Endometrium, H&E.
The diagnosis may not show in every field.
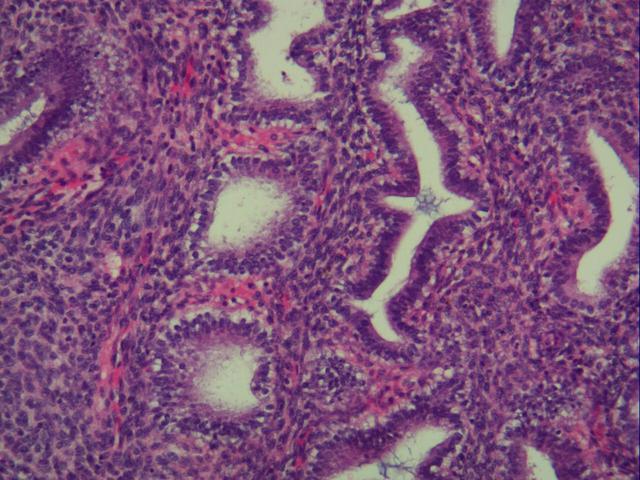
Diagnosis: normal endometrium, secretory (luteal) phase.